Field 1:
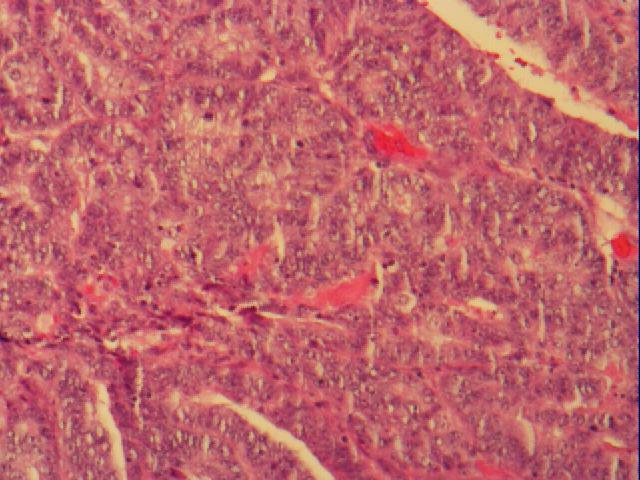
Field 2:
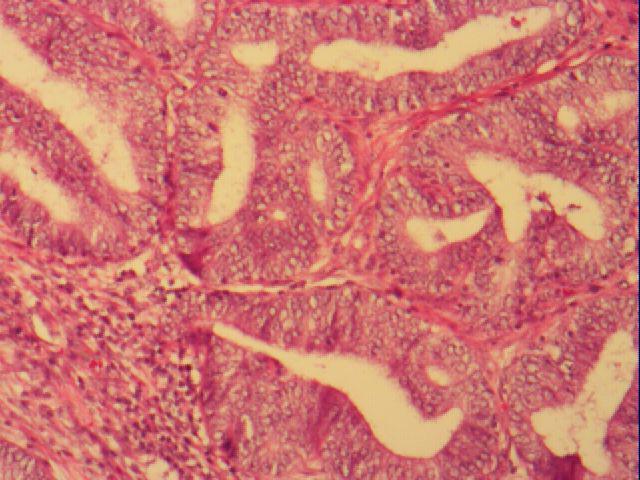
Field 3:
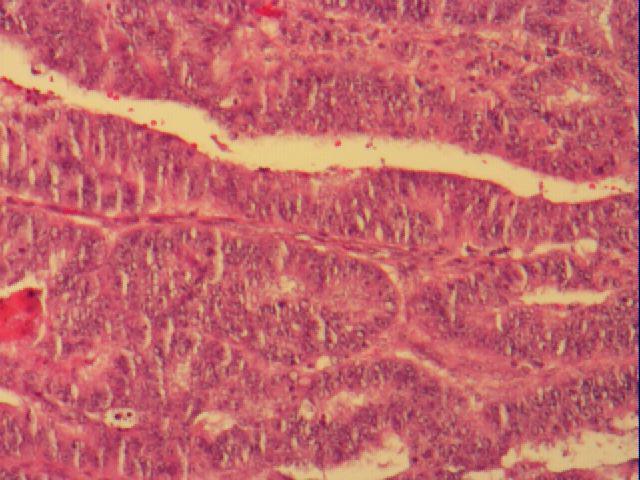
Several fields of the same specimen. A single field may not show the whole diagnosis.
Endometrial specimen from hysteroscopy or hysterectomy, H&E.
Appearances are of adenocarcinoma of the endometrium.